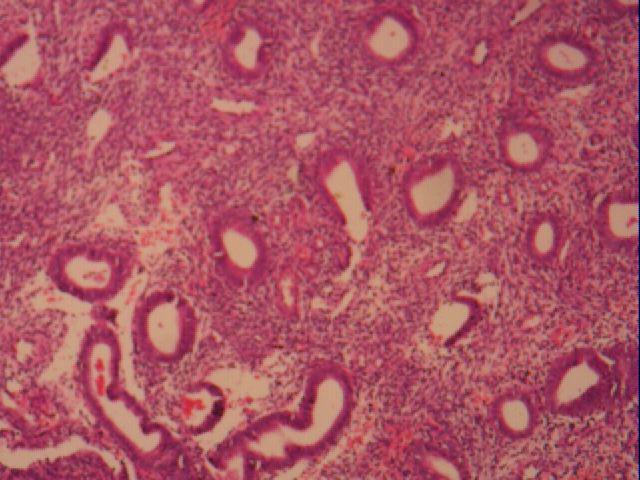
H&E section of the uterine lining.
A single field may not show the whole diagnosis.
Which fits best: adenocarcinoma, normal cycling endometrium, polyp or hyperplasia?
Polyp.